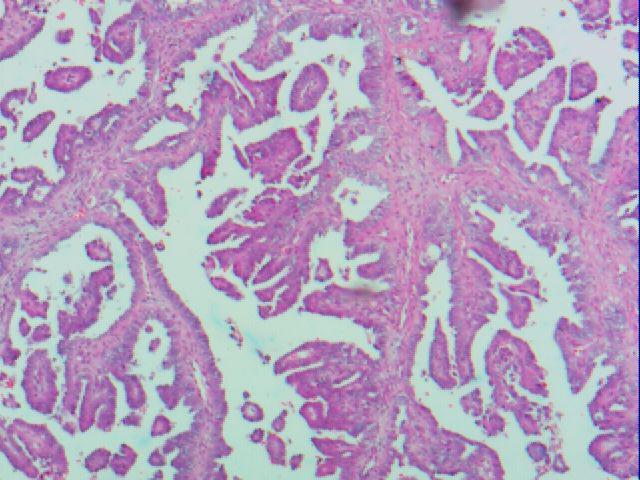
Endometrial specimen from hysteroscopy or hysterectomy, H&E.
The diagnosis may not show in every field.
The tissue shows adenocarcinoma of the endometrium.